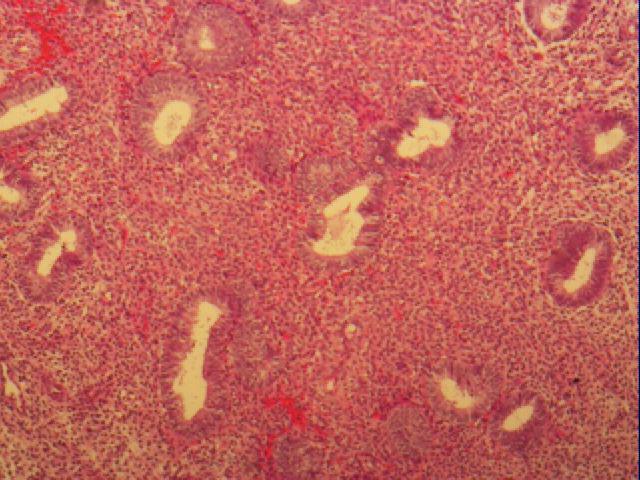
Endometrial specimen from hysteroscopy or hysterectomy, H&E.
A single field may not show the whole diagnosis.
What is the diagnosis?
Proliferative-phase endometrium.